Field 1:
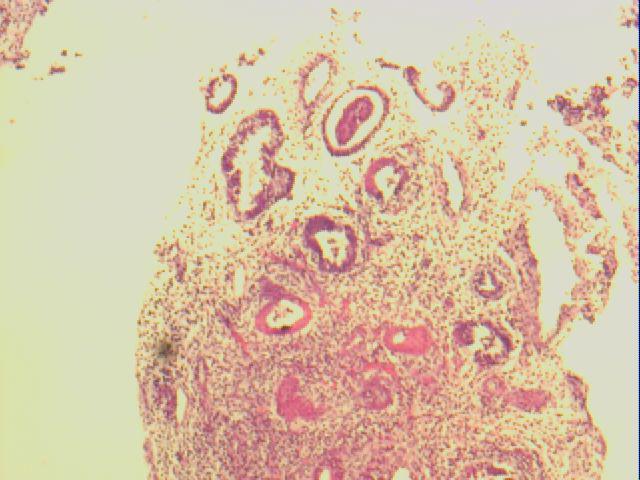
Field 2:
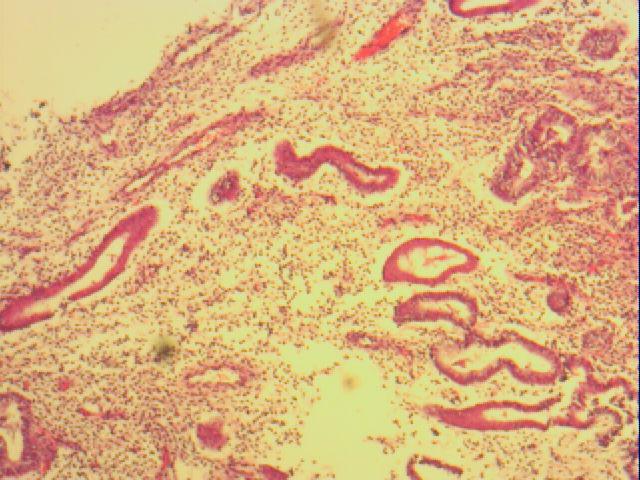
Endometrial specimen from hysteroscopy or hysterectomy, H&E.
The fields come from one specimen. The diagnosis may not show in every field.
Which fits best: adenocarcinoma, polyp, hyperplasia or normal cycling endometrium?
Polyp.